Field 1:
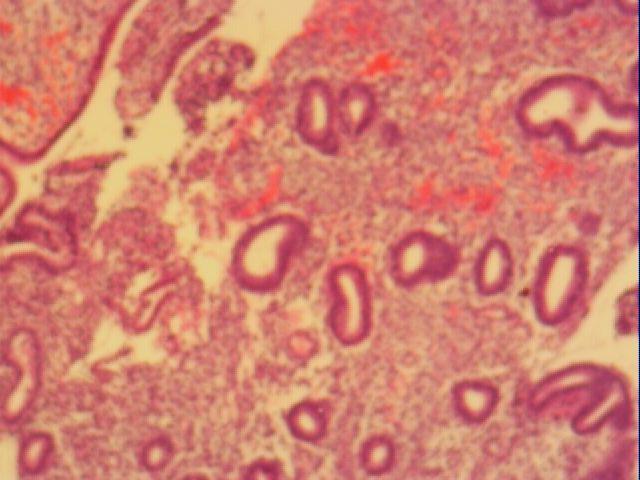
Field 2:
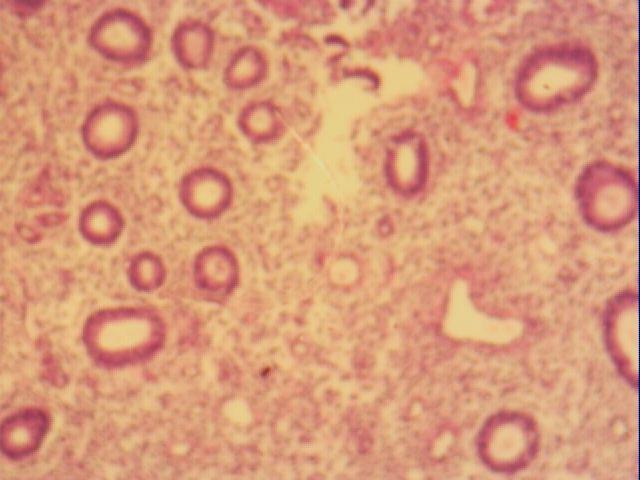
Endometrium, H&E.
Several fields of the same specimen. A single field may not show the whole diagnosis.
The tissue shows normal proliferative endometrium.